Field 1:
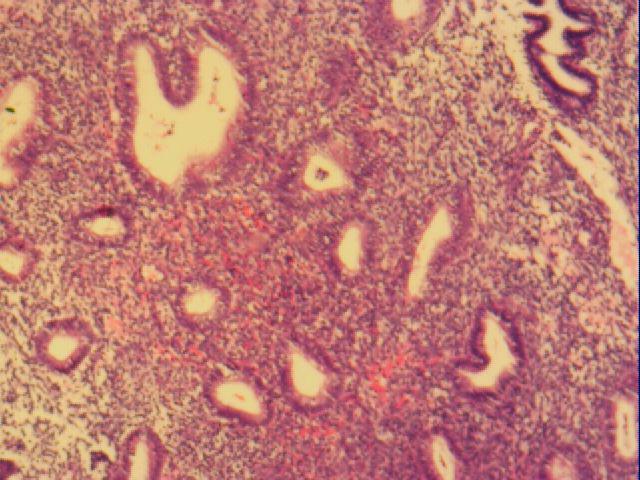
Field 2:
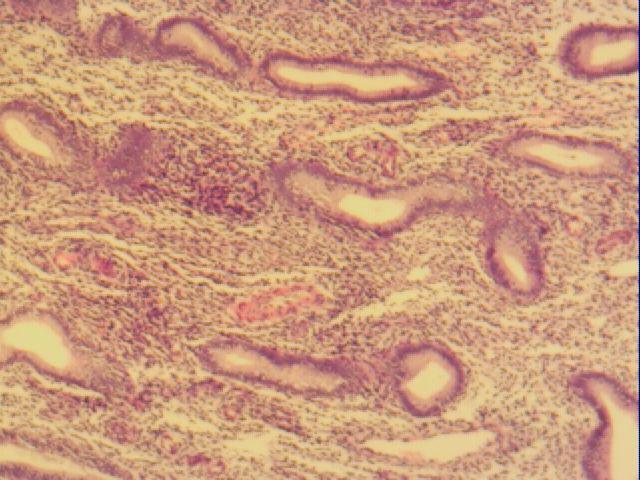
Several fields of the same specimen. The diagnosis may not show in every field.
Endometrial tissue, hematoxylin and eosin.
The findings are those of a benign endometrial polyp.